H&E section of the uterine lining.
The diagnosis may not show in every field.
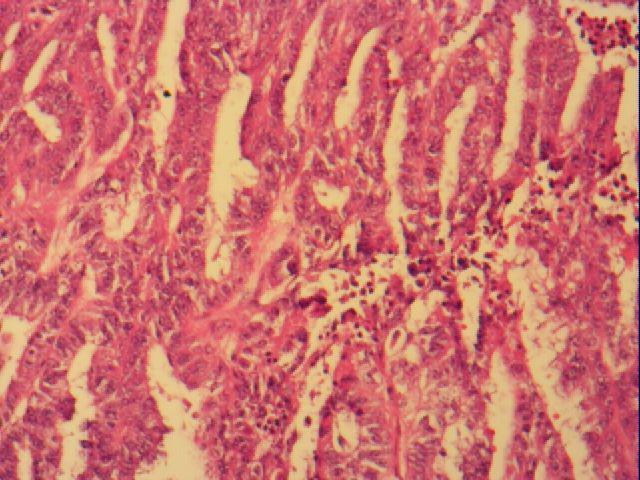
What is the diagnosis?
Endometrial adenocarcinoma.